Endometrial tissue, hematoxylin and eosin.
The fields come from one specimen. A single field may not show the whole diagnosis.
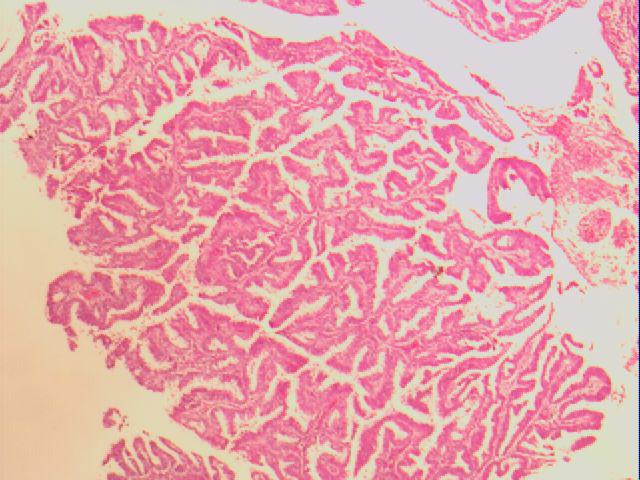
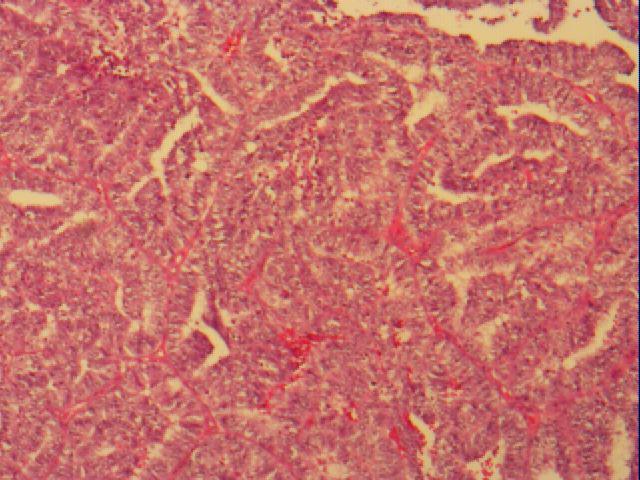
Diagnosis: adenocarcinoma of the endometrium.